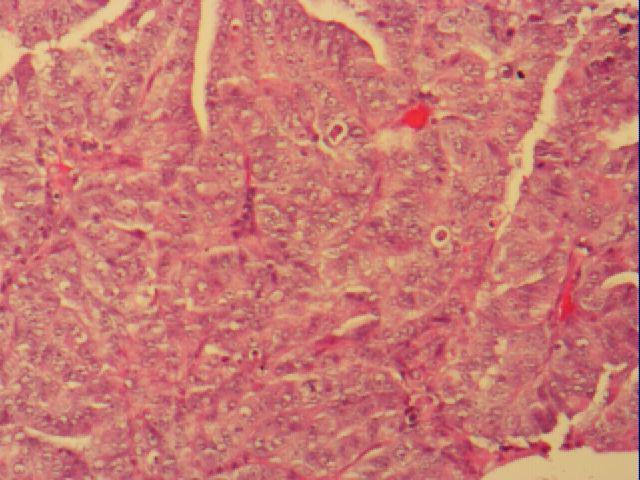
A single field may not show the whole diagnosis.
Endometrial specimen from hysteroscopy or hysterectomy, H&E.
The findings are those of adenocarcinoma of the endometrium.